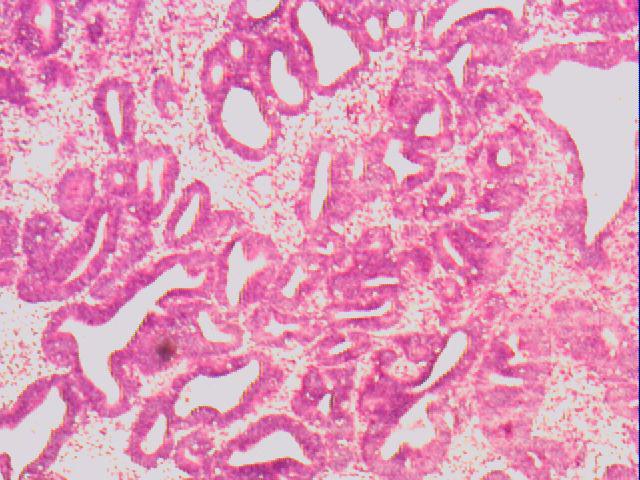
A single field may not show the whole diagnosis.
Endometrial specimen from hysteroscopy or hysterectomy, H&E.
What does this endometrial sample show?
Complex endometrial hyperplasia.